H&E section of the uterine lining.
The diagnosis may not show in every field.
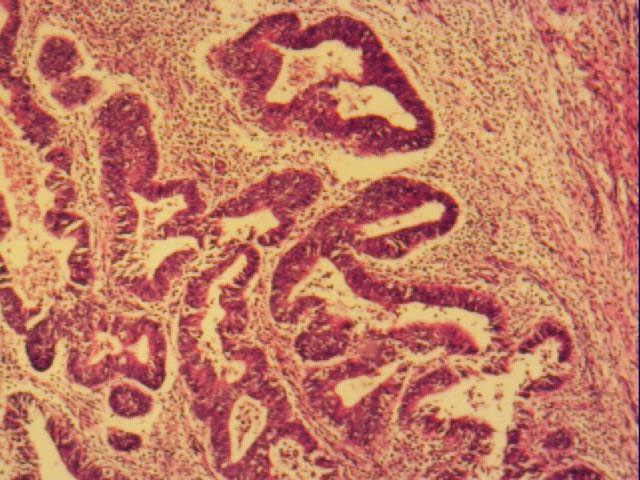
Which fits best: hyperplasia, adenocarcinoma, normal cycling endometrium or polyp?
Adenocarcinoma.